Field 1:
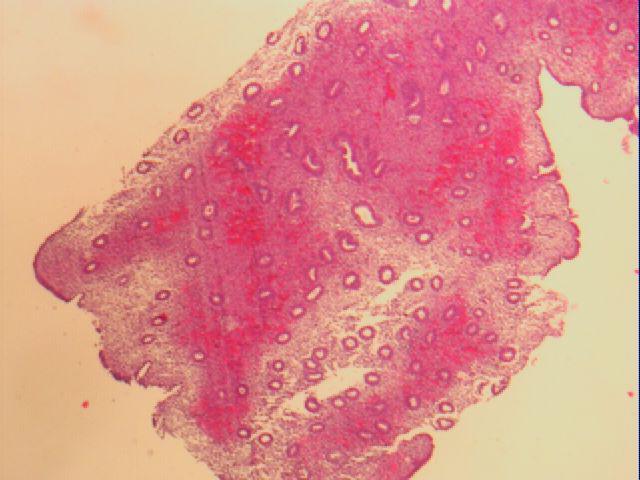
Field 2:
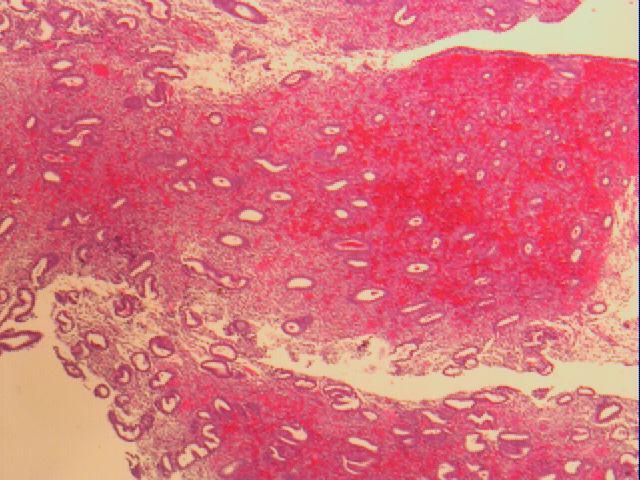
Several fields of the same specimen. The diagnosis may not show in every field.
Endometrium, H&E.
Appearances are of normal endometrium, proliferative (follicular) phase.